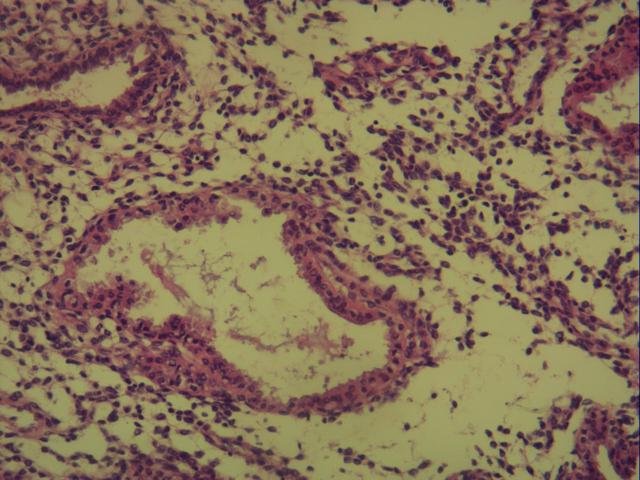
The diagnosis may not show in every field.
Endometrium, H&E.
Impression: secretory-phase endometrium.